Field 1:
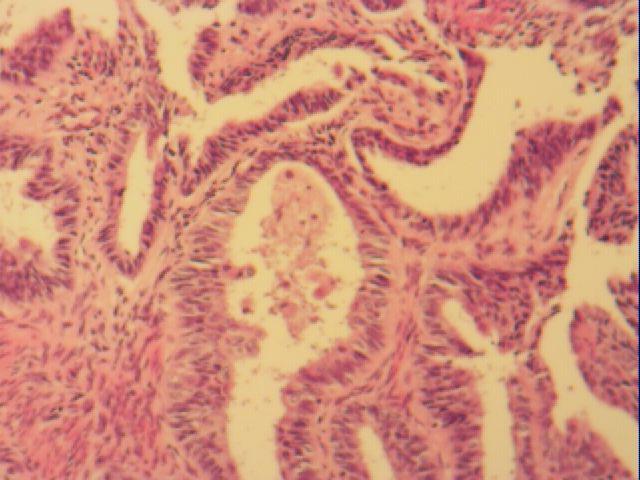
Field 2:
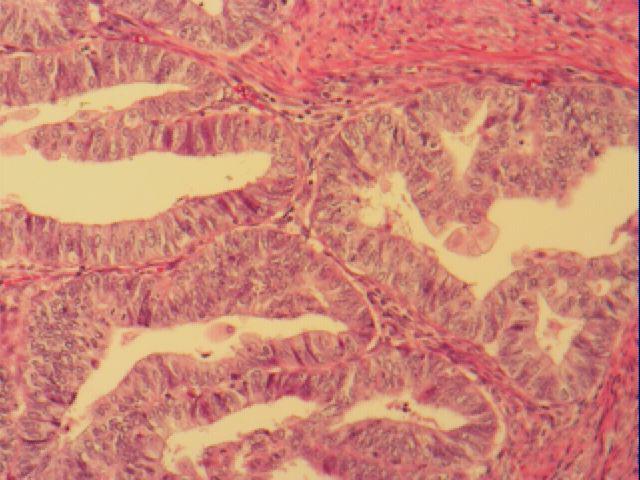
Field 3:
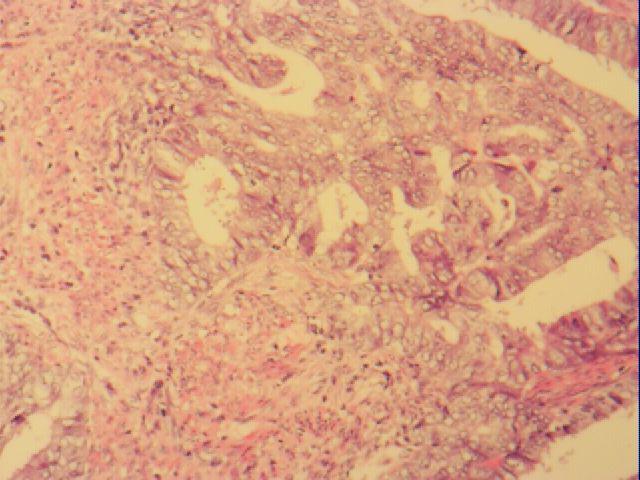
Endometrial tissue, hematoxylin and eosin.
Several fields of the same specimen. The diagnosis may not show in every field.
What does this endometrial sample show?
Endometrial adenocarcinoma.